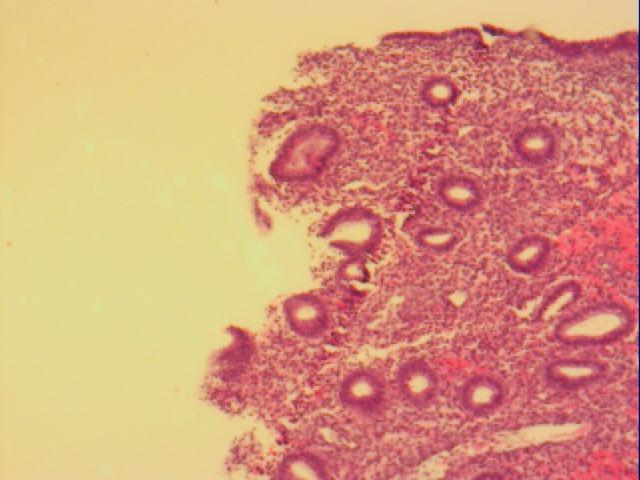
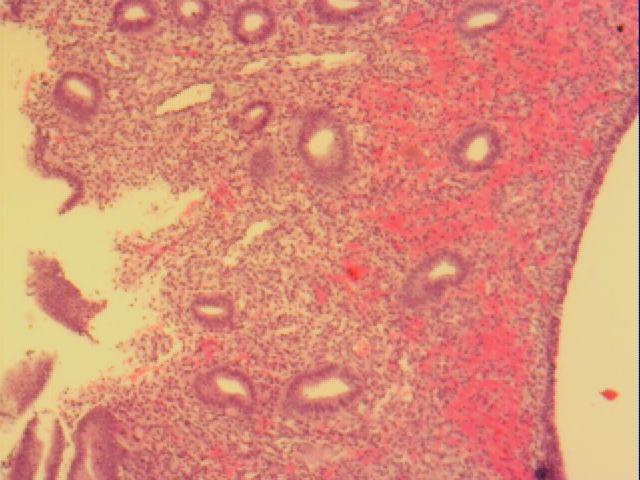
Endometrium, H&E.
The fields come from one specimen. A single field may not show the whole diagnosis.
Impression: proliferative-phase endometrium.